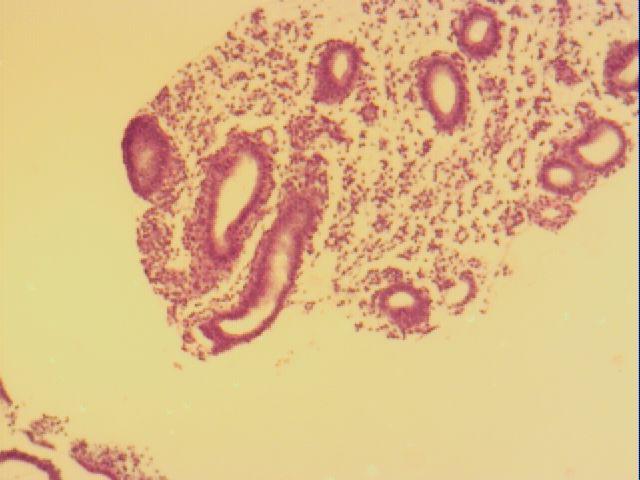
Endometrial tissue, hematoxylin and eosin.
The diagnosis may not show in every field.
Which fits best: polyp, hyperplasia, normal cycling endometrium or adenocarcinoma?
Normal cycling endometrium.
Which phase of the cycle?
Proliferative.